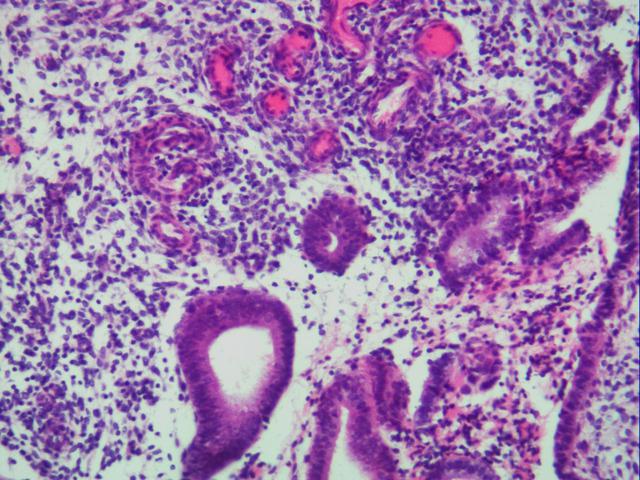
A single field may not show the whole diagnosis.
H&E section of the uterine lining.
Appearances are of a benign endometrial polyp.